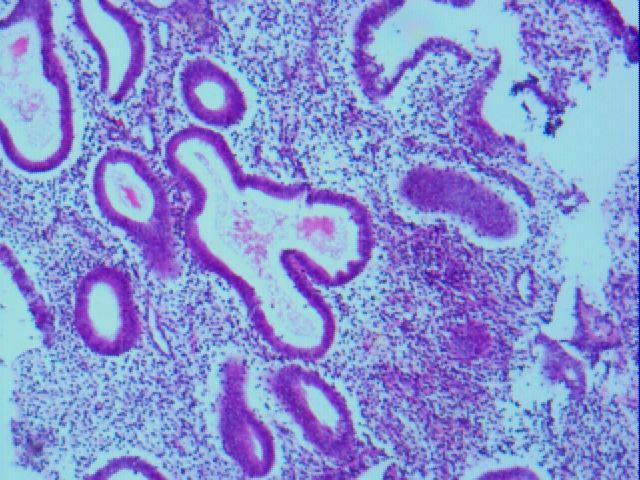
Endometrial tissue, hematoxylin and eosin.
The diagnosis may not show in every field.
Diagnosis: benign endometrial polyp.